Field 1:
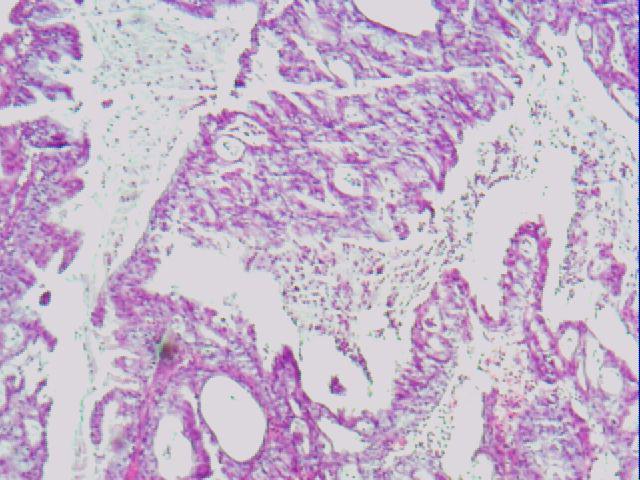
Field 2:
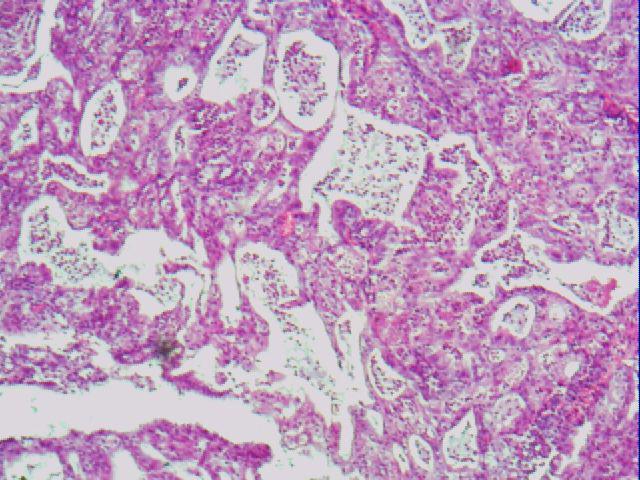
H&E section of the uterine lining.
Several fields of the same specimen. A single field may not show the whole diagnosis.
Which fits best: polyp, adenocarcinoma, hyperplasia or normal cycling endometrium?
Adenocarcinoma.